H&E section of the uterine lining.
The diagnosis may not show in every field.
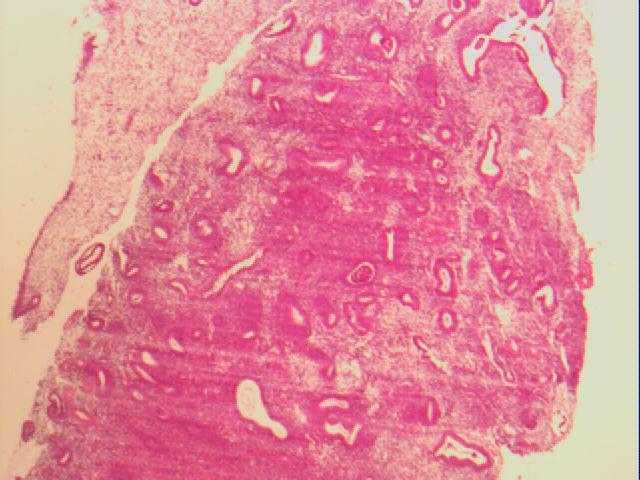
The tissue shows an endometrial polyp.